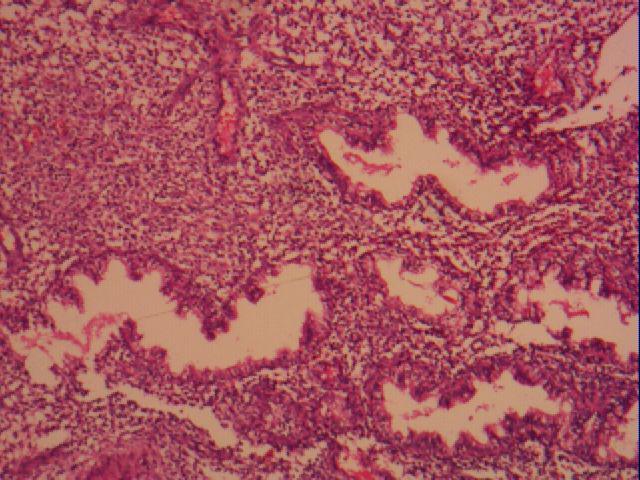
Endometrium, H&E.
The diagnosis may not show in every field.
Diagnosis: normal secretory endometrium.